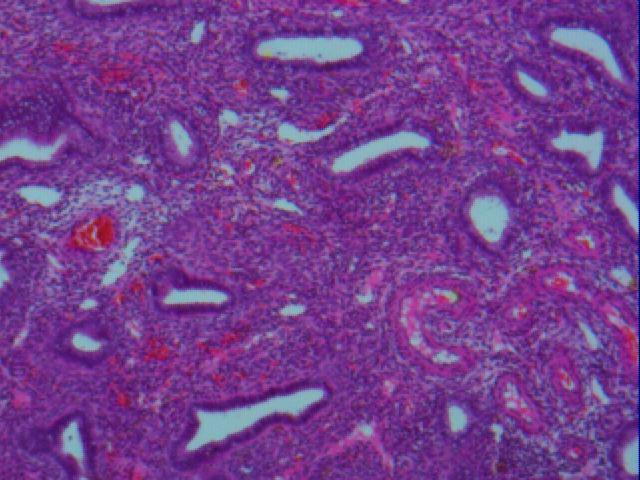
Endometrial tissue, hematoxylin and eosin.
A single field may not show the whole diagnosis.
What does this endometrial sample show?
Benign endometrial polyp.